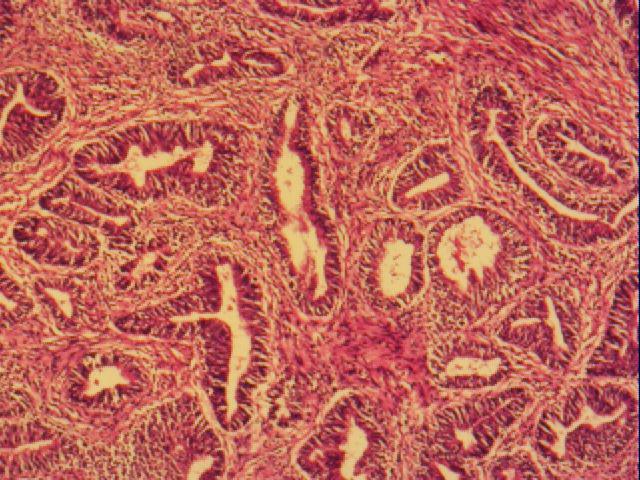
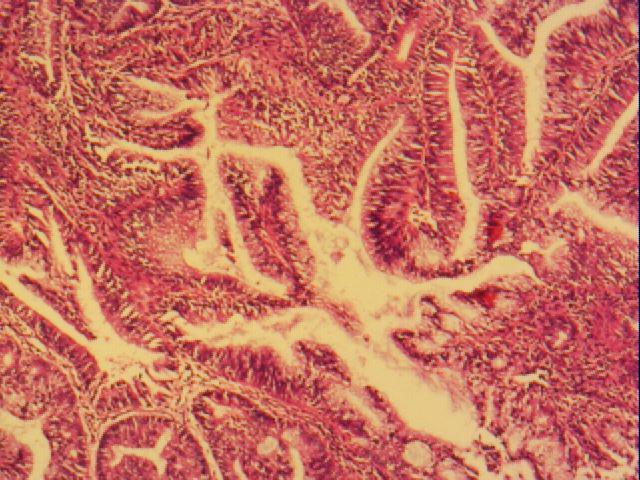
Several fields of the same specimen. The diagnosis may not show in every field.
Endometrial specimen from hysteroscopy or hysterectomy, H&E.
Diagnosis: adenocarcinoma of the endometrium.